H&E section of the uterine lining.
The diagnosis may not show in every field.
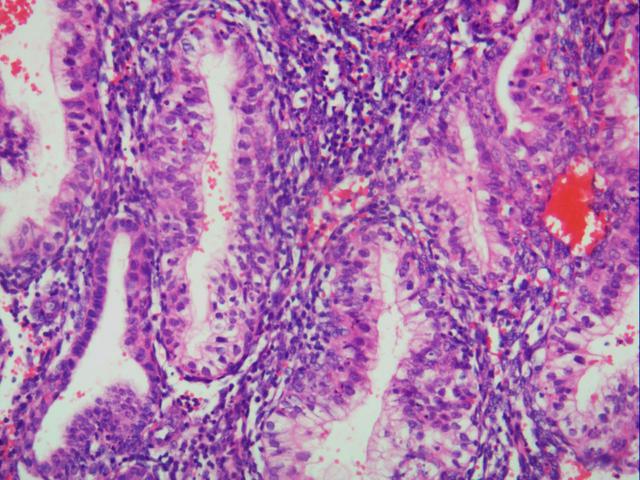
Diagnosis: normal endometrium, secretory (luteal) phase.